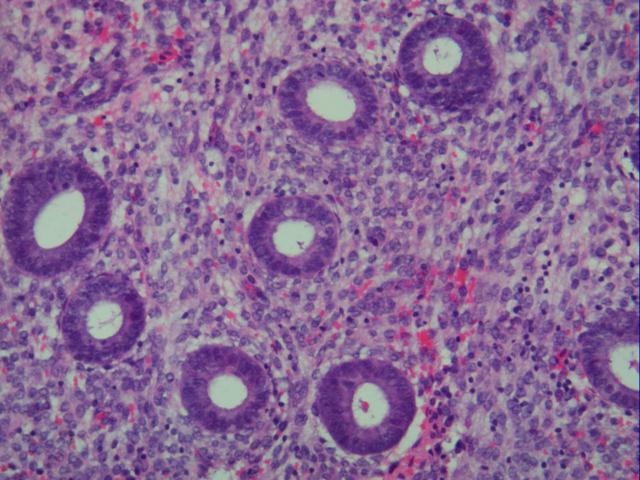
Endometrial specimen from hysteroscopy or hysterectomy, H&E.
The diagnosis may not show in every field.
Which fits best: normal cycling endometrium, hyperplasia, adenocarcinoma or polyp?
Normal cycling endometrium.
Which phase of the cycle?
Proliferative.